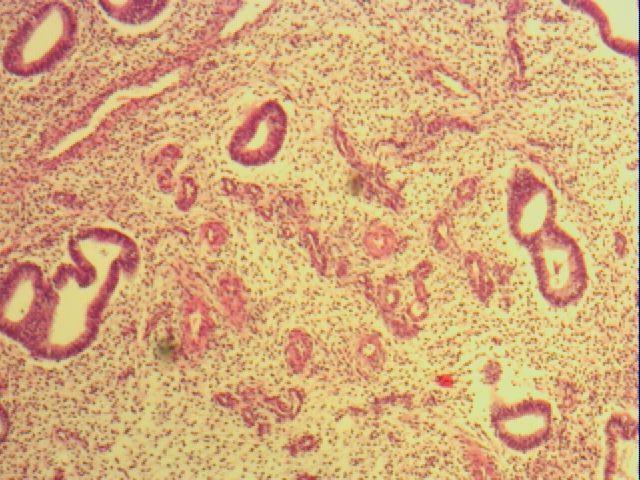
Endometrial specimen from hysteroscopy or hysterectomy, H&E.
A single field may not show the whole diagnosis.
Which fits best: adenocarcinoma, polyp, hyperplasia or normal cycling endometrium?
Normal cycling endometrium.
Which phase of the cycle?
Proliferative.